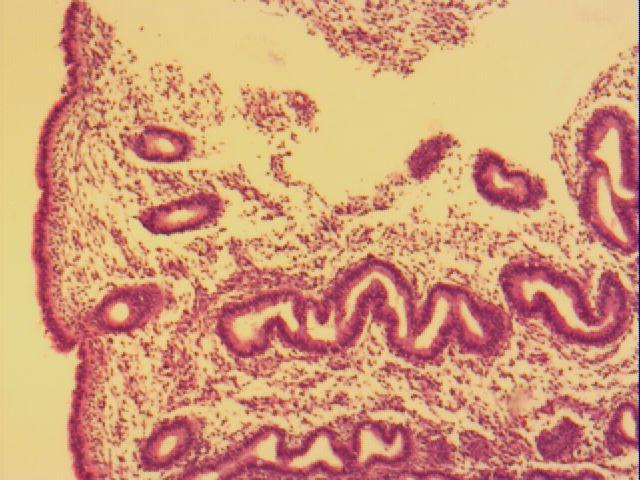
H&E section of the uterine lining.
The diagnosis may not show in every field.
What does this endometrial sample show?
Normal endometrium, secretory (luteal) phase.